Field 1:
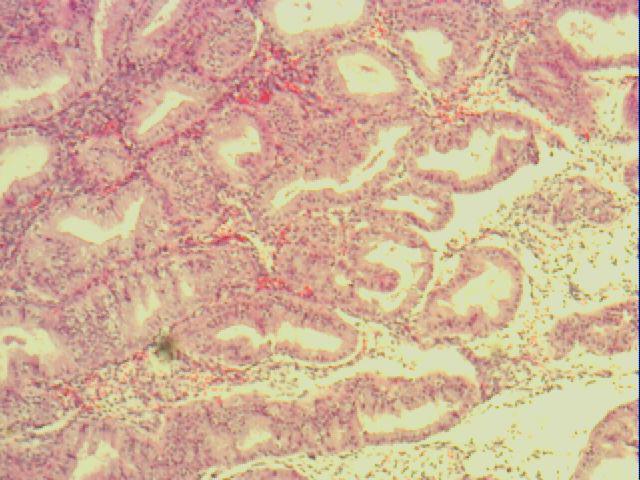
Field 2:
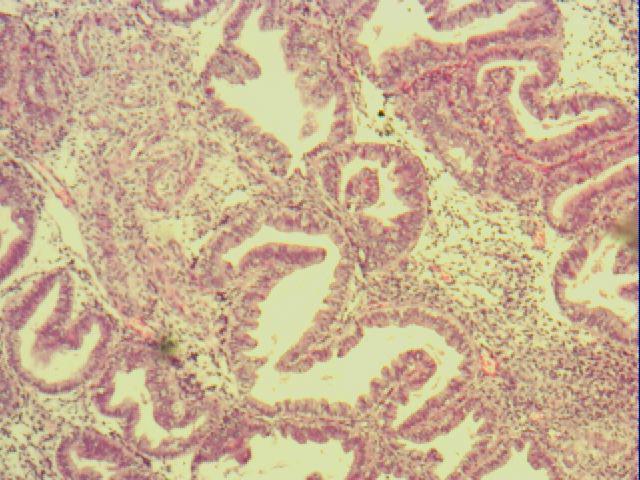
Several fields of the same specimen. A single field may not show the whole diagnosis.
H&E section of the uterine lining.
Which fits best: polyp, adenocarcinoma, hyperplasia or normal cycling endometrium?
Normal cycling endometrium.
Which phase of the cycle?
Secretory.